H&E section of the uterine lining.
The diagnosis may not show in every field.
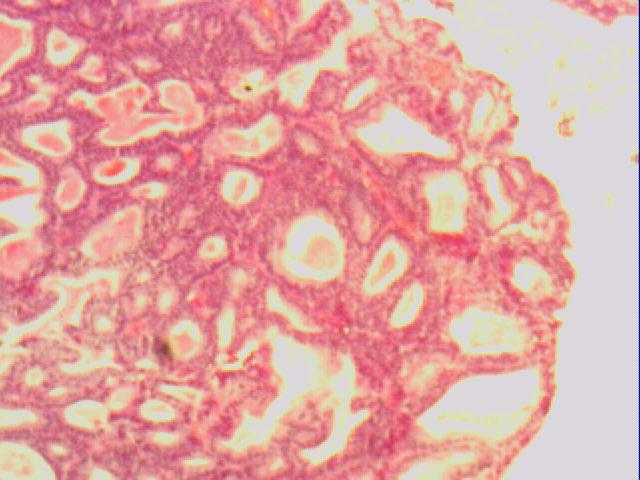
Diagnosis: complex endometrial hyperplasia.